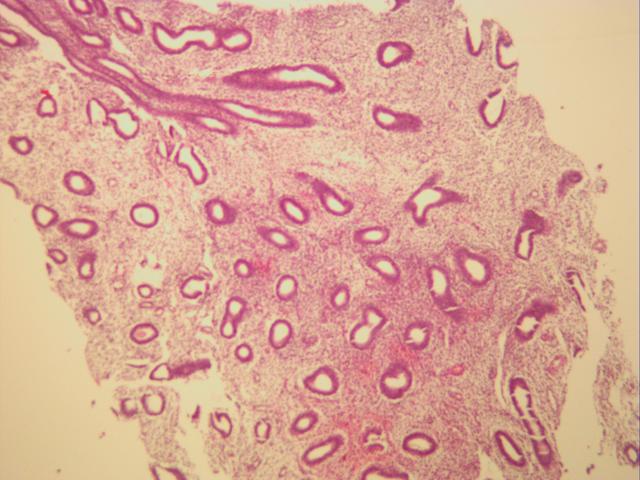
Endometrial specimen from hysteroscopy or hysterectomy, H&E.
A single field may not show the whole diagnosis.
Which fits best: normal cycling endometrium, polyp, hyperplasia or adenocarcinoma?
Normal cycling endometrium.
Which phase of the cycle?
Proliferative.